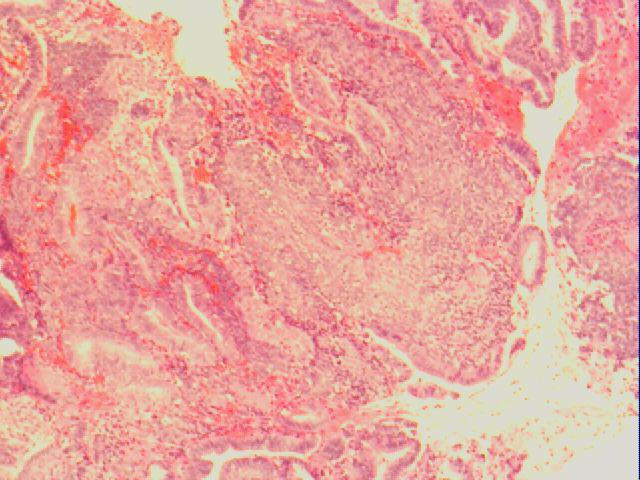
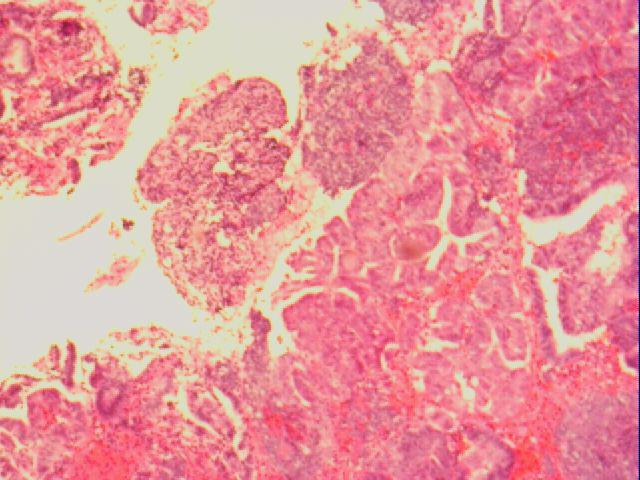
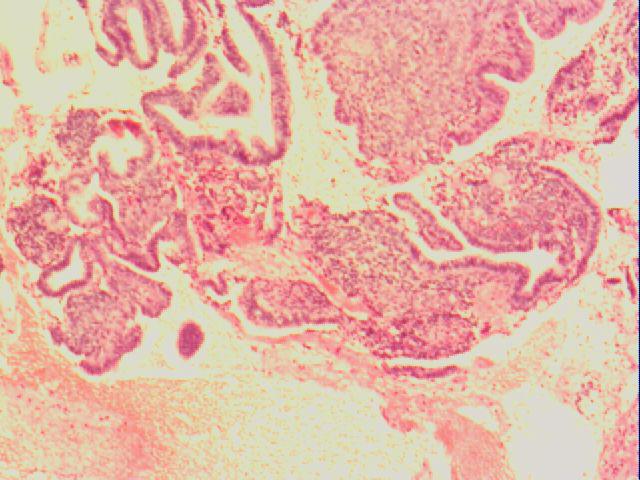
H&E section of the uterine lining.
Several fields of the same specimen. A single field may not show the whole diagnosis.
Diagnosis: complex endometrial hyperplasia.